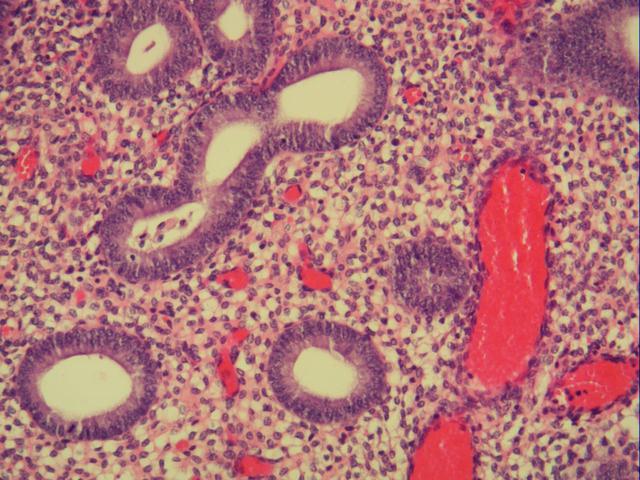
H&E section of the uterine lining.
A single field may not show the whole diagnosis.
The findings are those of normal endometrium, proliferative (follicular) phase.